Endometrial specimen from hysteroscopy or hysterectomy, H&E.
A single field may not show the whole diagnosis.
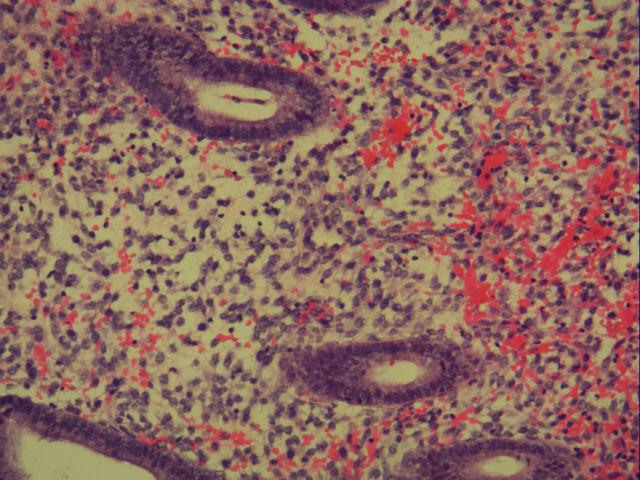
Appearances are of normal proliferative endometrium.